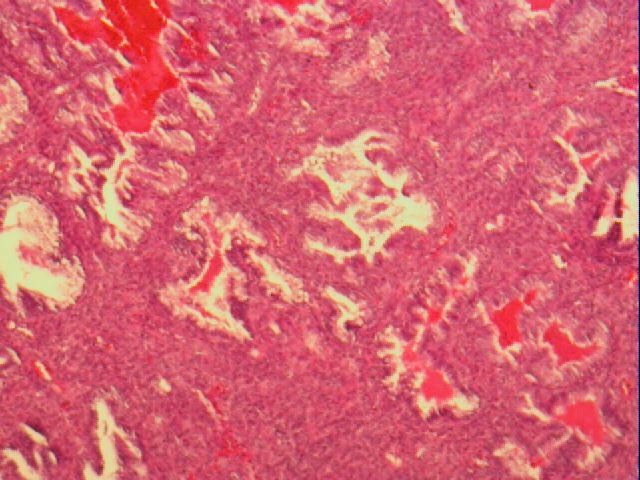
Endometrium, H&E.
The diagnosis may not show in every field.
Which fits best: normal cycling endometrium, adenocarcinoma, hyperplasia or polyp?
Normal cycling endometrium.
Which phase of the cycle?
Secretory.